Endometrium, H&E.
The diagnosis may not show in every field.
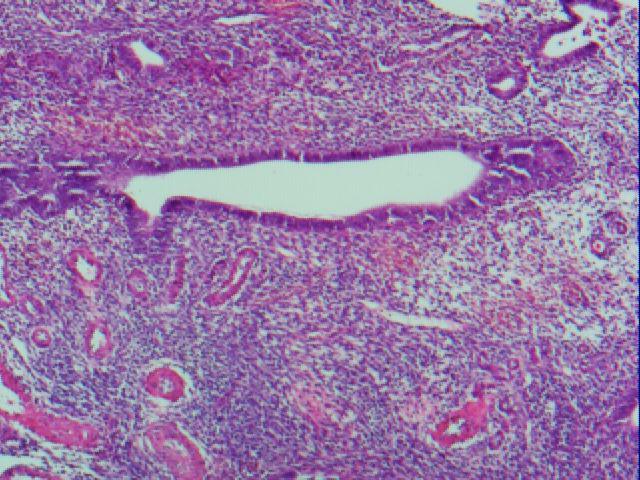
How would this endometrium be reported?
Endometrial polyp.